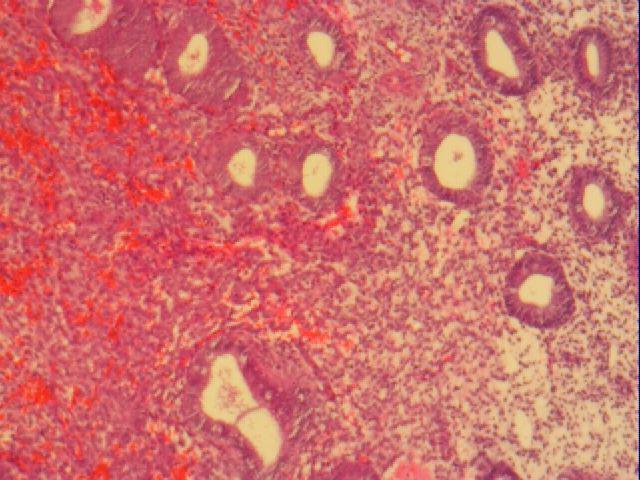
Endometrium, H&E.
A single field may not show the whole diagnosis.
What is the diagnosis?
Normal proliferative endometrium.